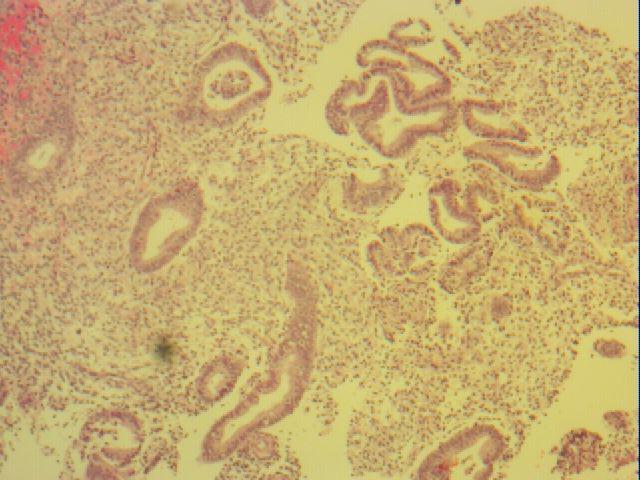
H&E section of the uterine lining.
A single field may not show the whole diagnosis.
The tissue shows an endometrial polyp.